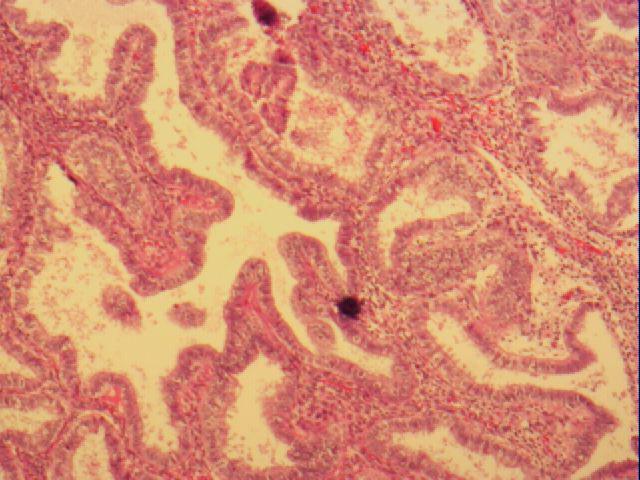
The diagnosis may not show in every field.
Endometrial tissue, hematoxylin and eosin.
Impression: secretory-phase endometrium.